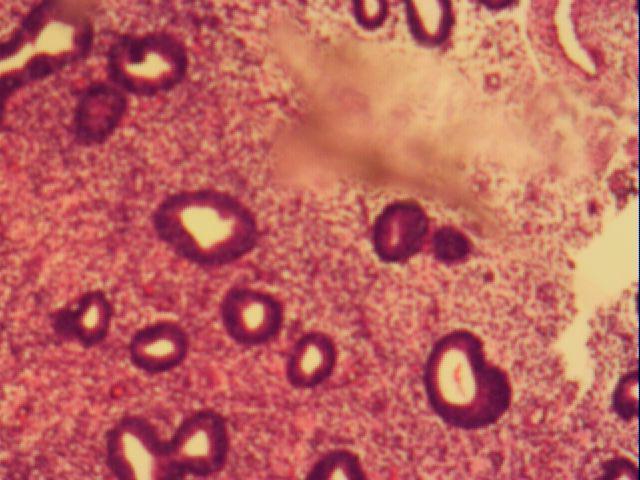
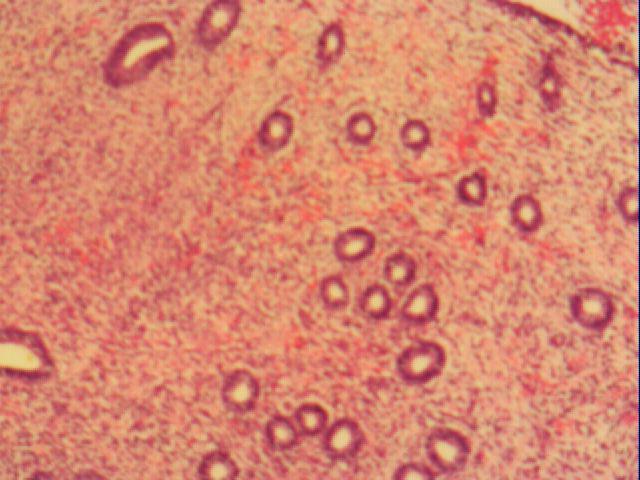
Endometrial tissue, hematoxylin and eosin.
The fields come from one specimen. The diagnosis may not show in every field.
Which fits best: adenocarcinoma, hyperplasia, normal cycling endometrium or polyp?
Normal cycling endometrium.
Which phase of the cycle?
Proliferative.